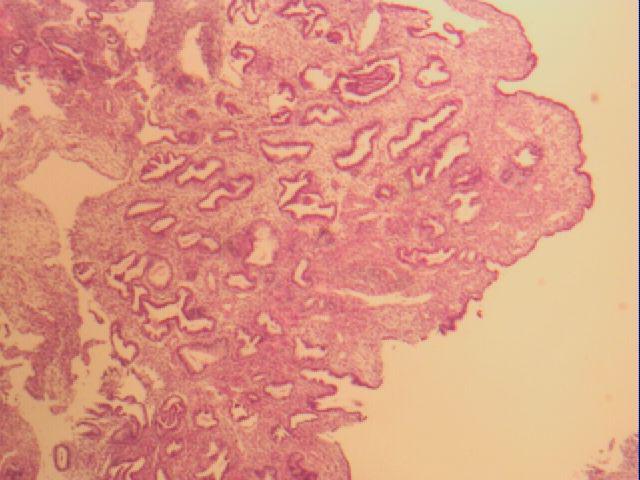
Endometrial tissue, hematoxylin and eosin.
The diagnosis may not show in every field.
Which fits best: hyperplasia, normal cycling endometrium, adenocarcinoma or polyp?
Normal cycling endometrium.
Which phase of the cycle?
Secretory.